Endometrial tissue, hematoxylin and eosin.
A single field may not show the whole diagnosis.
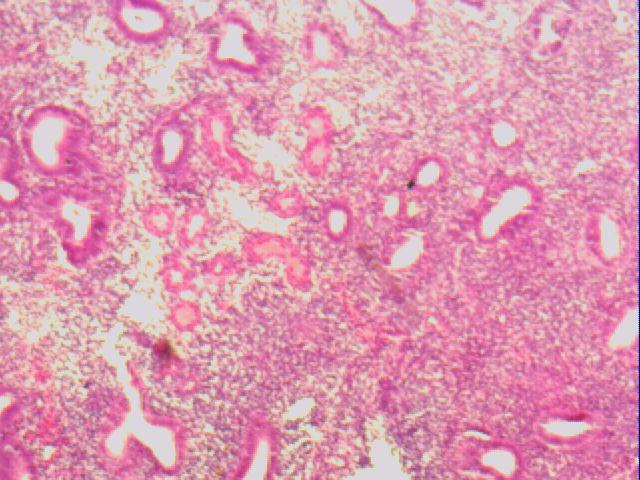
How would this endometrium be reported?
Normal endometrium, proliferative (follicular) phase.